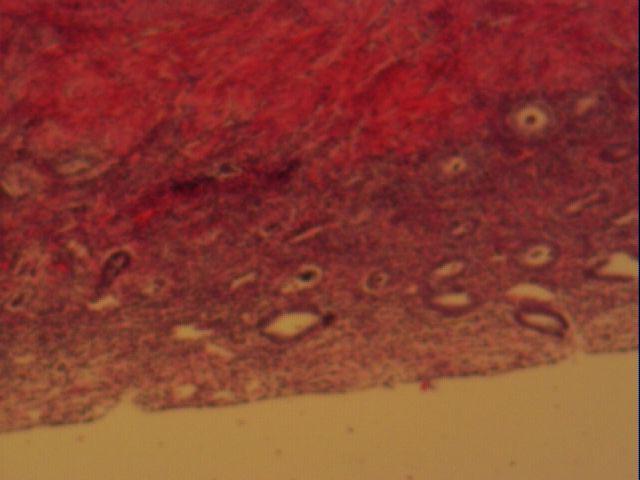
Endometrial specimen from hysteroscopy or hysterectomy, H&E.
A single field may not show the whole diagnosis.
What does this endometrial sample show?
Proliferative-phase endometrium.